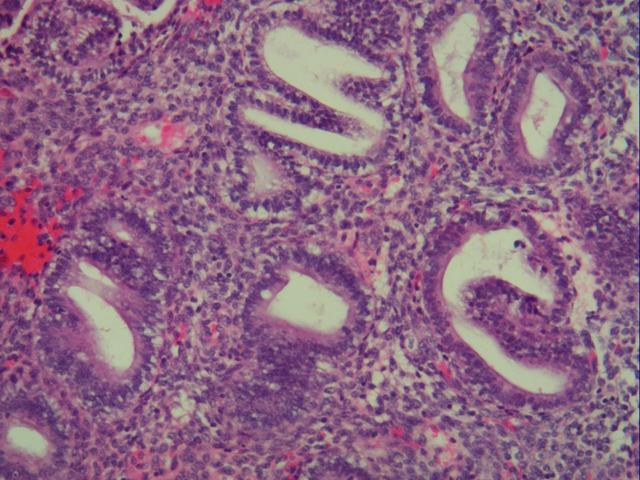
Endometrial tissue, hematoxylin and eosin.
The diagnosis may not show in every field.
Impression: secretory-phase endometrium.